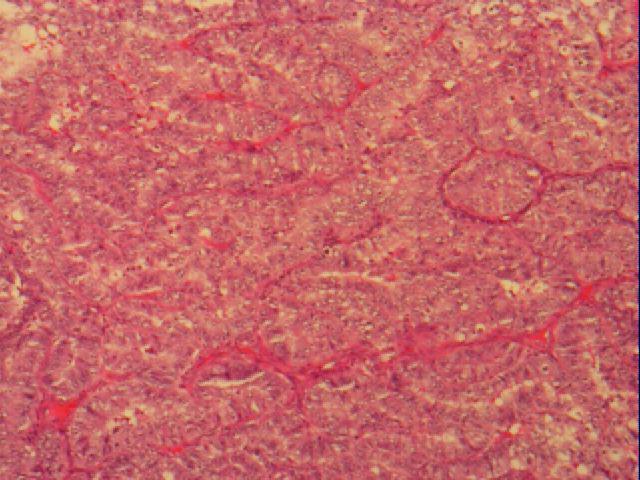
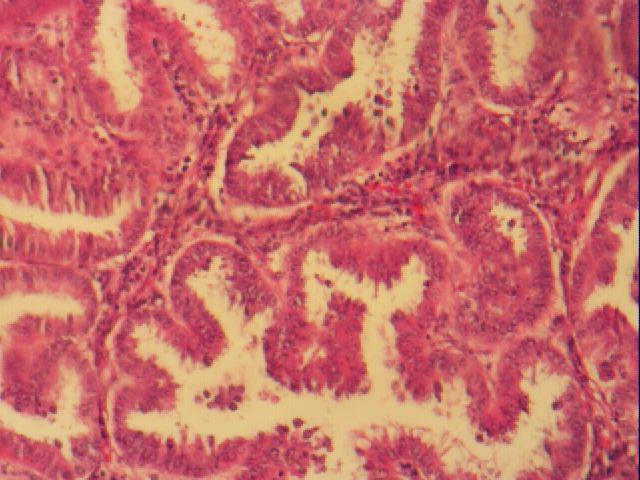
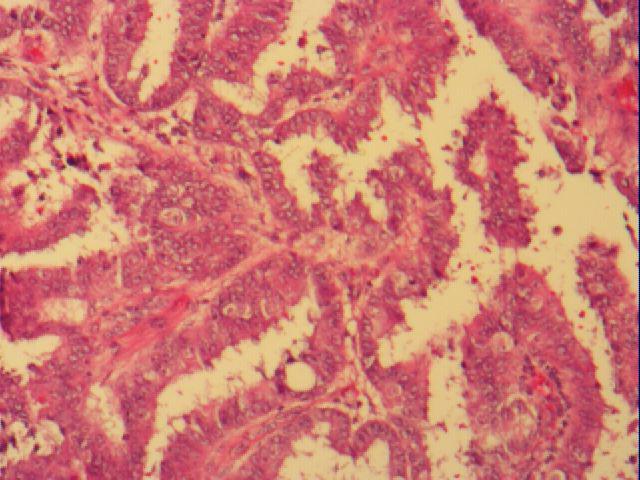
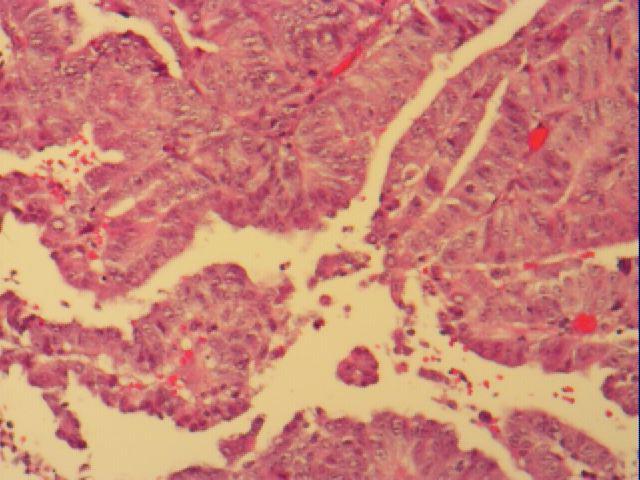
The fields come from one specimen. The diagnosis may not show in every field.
H&E section of the uterine lining.
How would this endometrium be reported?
Endometrial adenocarcinoma.